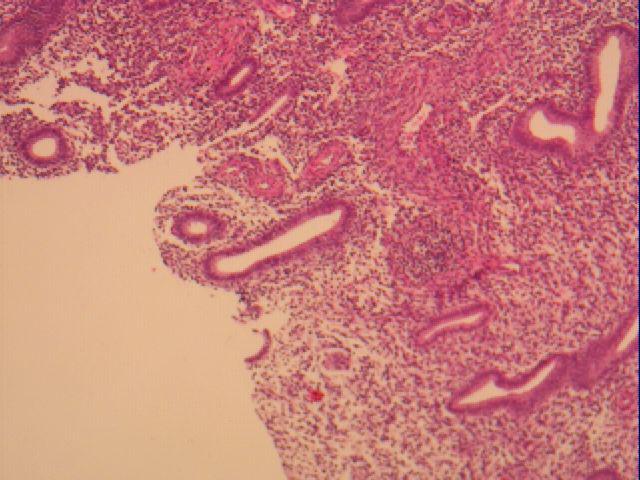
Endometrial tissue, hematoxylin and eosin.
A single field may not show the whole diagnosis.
Impression: benign endometrial polyp.